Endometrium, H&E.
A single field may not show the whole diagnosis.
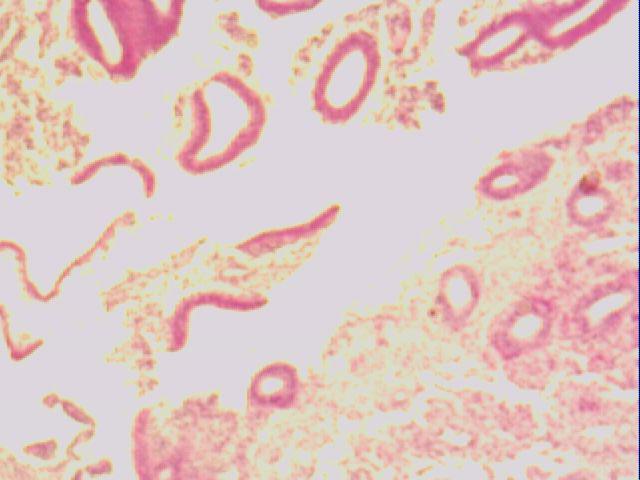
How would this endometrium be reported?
Normal proliferative endometrium.